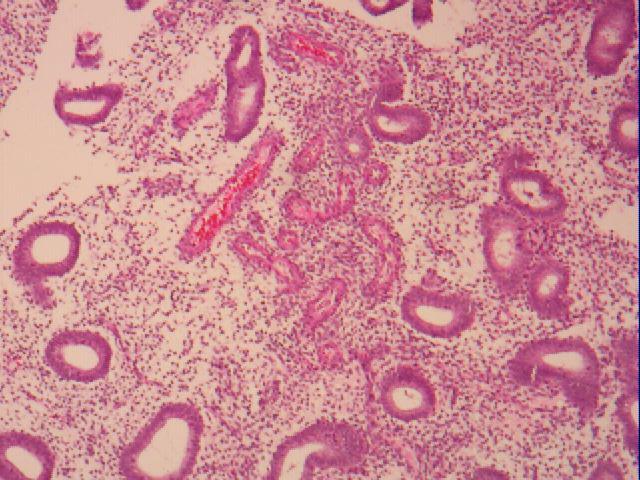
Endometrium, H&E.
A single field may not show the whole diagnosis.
Impression: benign endometrial polyp.